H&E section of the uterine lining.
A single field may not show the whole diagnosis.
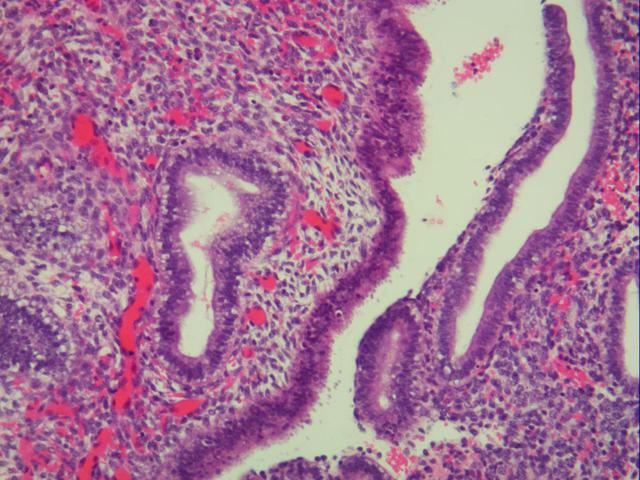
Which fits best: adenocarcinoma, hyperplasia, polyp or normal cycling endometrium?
Normal cycling endometrium.
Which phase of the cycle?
Secretory.